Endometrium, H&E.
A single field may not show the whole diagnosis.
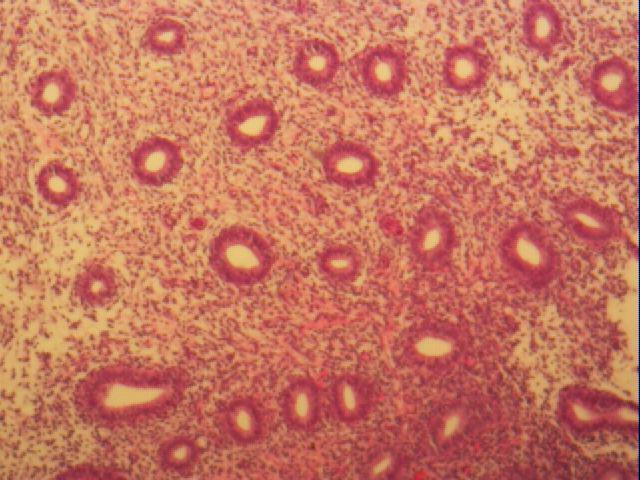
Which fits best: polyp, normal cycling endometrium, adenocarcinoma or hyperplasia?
Normal cycling endometrium.
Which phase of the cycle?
Proliferative.